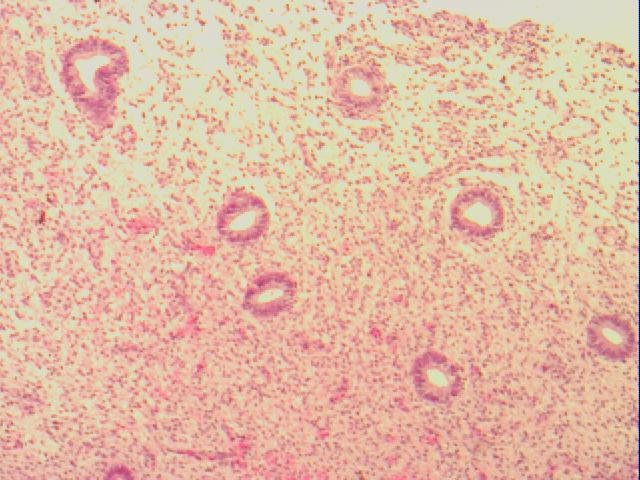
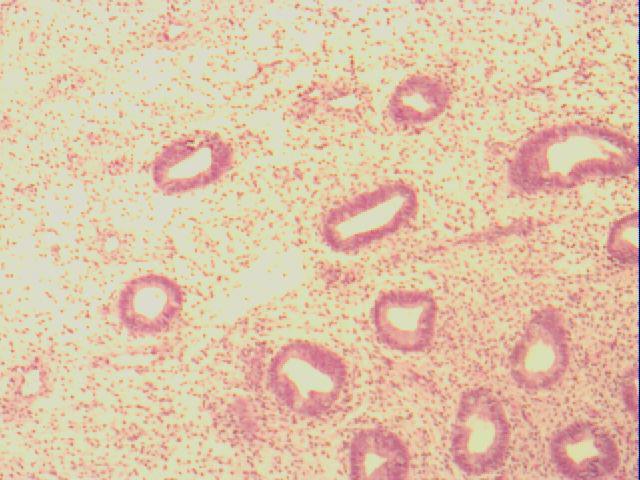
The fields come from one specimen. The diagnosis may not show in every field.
Endometrium, H&E.
Impression: proliferative-phase endometrium.